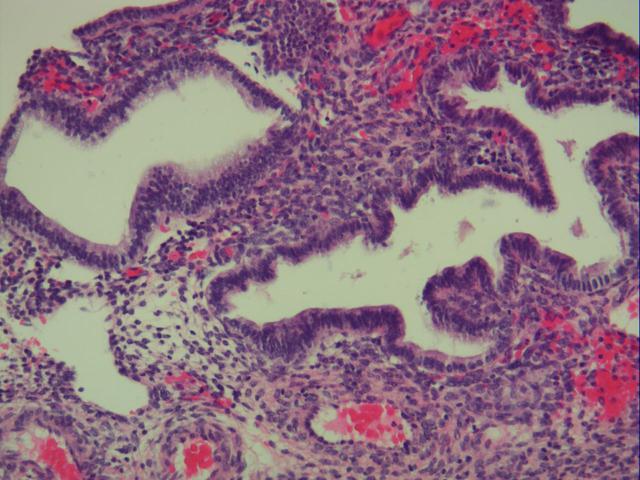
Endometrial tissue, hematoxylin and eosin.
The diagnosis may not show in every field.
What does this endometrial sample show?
Normal endometrium, secretory (luteal) phase.